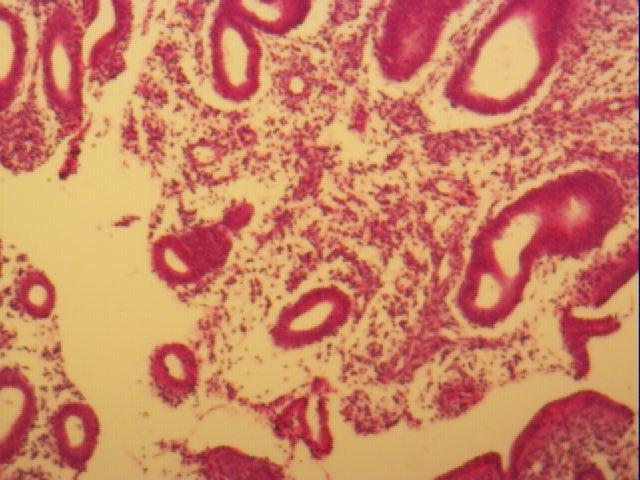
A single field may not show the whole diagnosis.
Endometrial specimen from hysteroscopy or hysterectomy, H&E.
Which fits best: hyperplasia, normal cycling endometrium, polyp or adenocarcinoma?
Normal cycling endometrium.
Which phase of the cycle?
Proliferative.